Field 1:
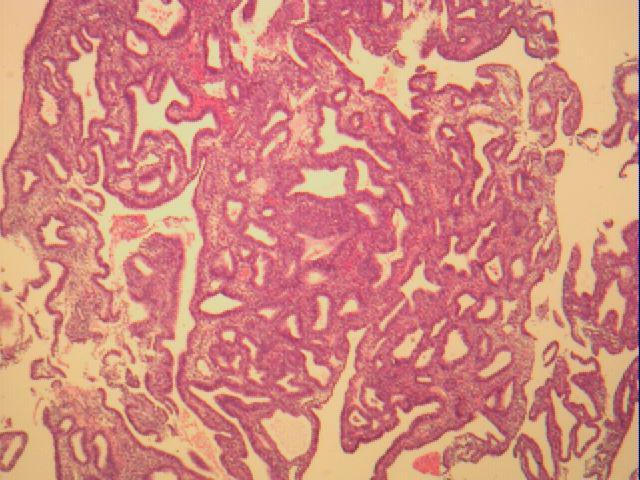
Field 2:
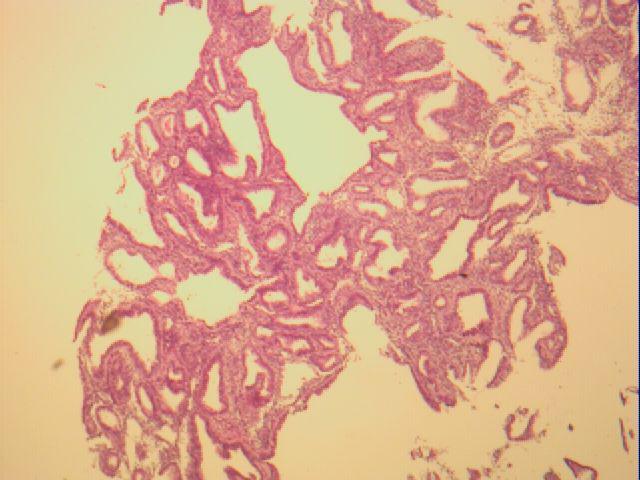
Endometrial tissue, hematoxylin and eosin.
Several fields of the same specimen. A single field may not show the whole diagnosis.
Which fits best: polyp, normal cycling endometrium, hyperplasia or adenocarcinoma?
Hyperplasia.
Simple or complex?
Complex.